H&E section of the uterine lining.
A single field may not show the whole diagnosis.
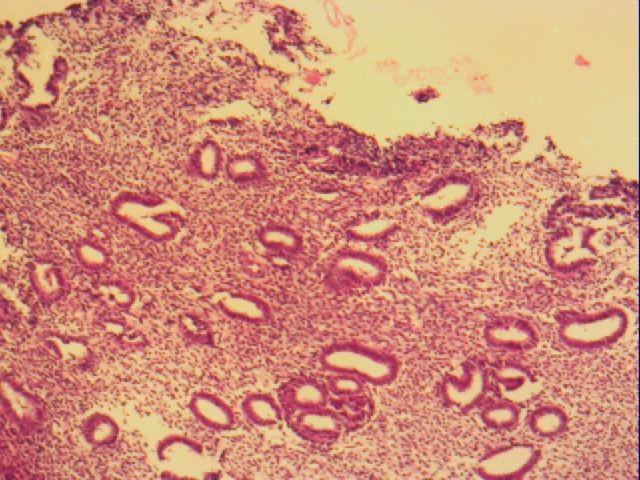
Diagnosis: normal proliferative endometrium.